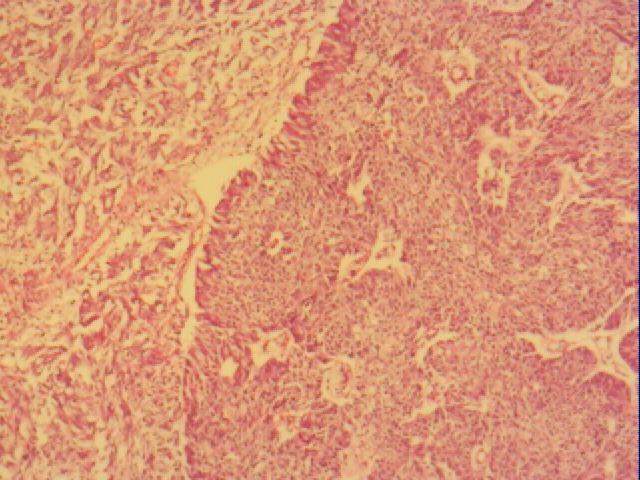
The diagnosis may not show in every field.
Endometrium, H&E.
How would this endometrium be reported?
Endometrial adenocarcinoma.